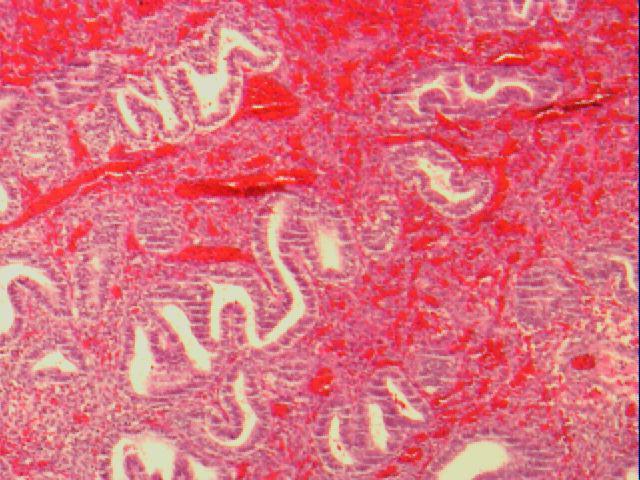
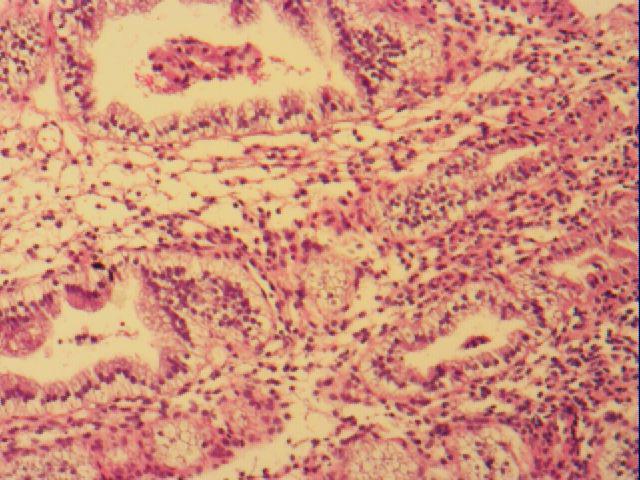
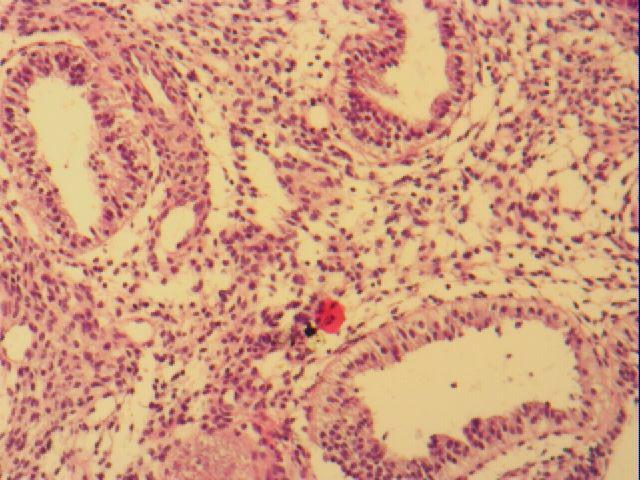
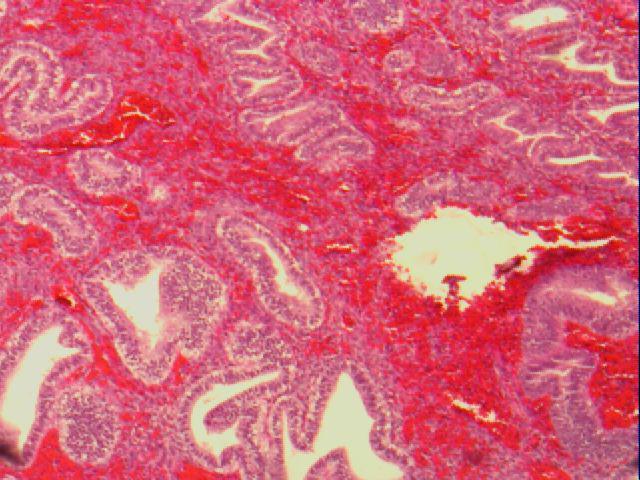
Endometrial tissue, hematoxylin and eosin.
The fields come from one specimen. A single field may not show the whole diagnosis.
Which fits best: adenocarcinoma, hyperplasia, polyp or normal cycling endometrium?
Normal cycling endometrium.
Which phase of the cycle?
Secretory.